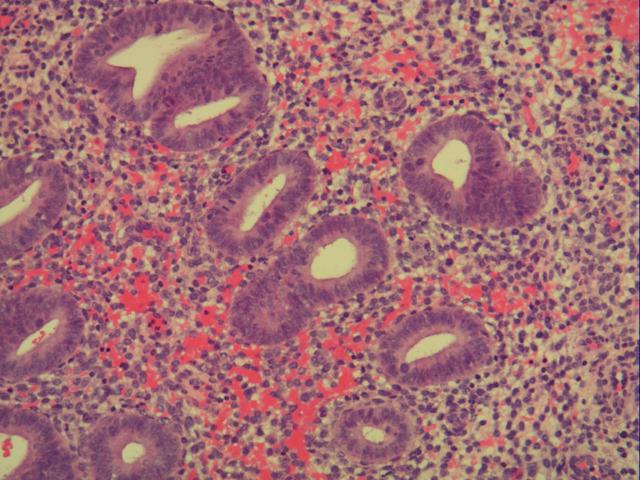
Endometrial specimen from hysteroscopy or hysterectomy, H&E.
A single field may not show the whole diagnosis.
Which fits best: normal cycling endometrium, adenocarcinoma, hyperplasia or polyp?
Normal cycling endometrium.
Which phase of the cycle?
Proliferative.